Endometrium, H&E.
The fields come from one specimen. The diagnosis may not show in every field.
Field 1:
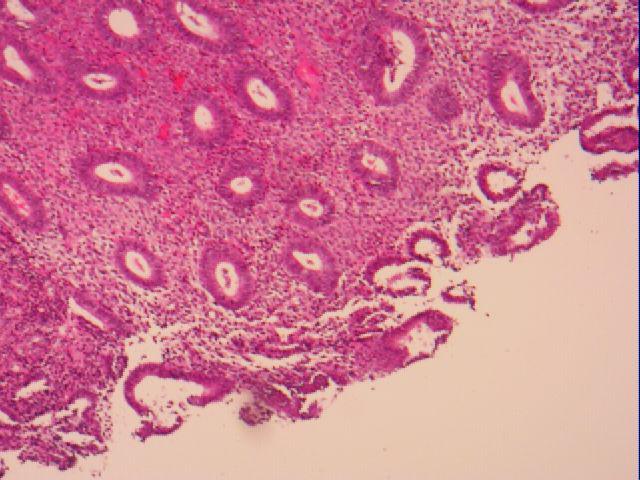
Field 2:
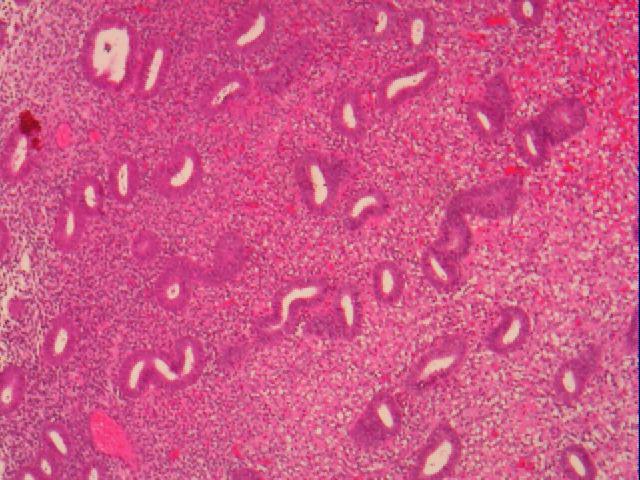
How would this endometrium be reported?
Benign endometrial polyp.